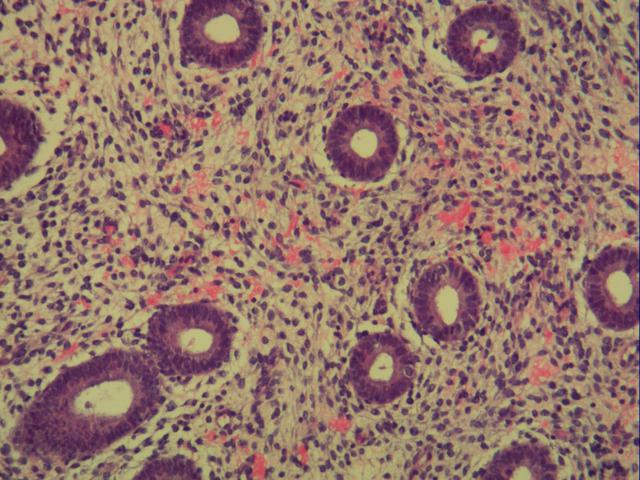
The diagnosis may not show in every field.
Endometrial specimen from hysteroscopy or hysterectomy, H&E.
Appearances are of proliferative-phase endometrium.